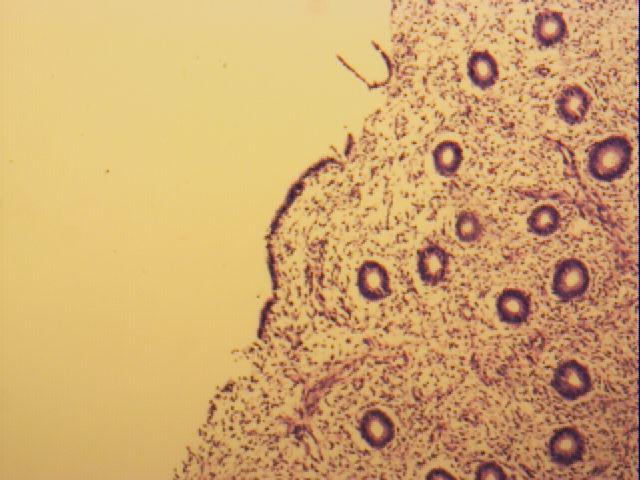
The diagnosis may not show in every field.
Endometrium, H&E.
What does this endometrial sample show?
Normal proliferative endometrium.